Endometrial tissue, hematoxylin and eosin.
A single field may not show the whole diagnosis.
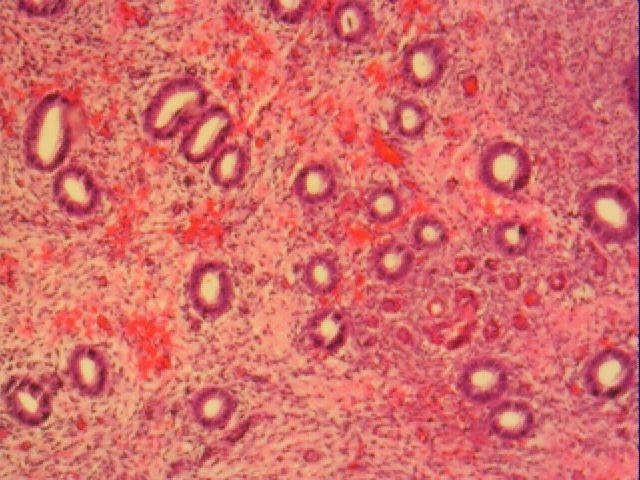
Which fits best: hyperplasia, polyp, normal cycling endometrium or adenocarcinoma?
Normal cycling endometrium.
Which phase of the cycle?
Proliferative.